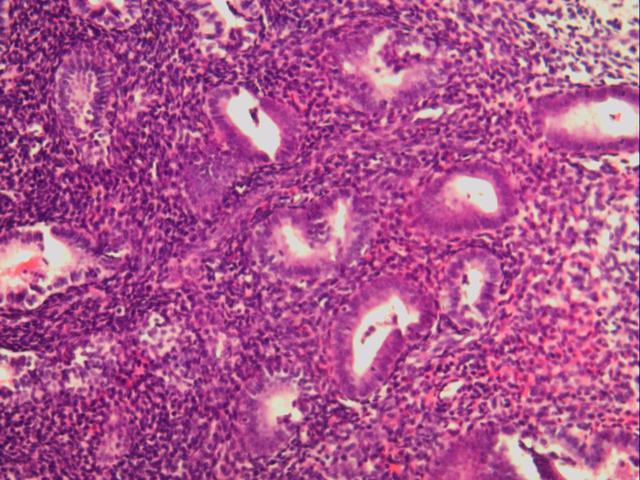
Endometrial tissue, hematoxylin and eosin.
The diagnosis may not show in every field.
Appearances are of an endometrial polyp.